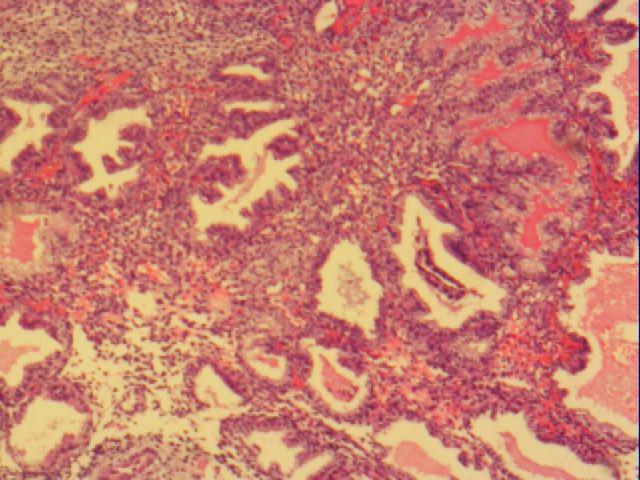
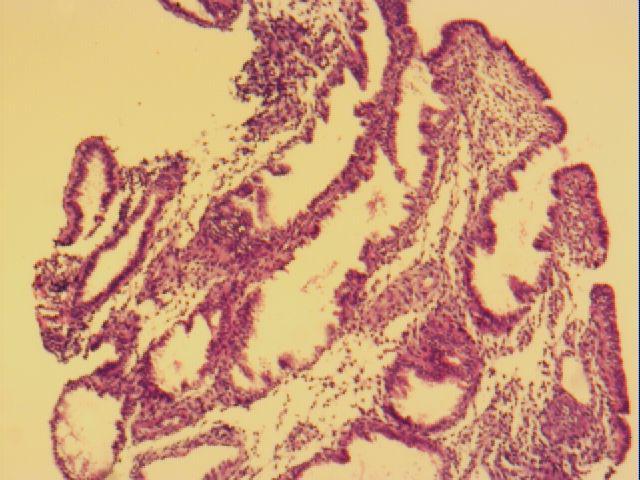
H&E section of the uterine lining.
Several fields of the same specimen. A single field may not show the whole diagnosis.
Impression: normal endometrium, secretory (luteal) phase.